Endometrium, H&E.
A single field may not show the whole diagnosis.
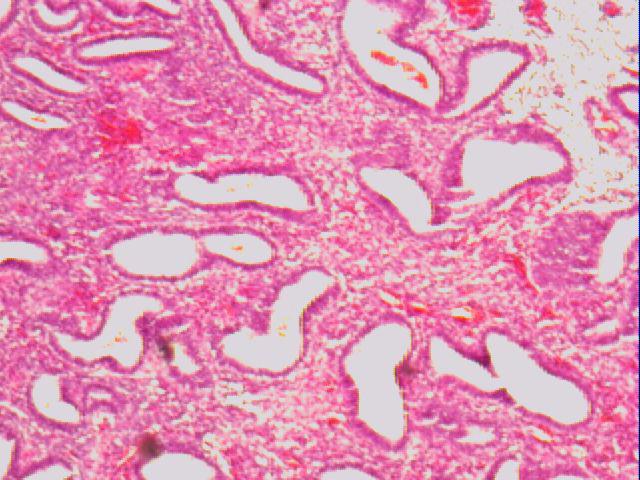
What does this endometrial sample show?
Normal endometrium, secretory (luteal) phase.